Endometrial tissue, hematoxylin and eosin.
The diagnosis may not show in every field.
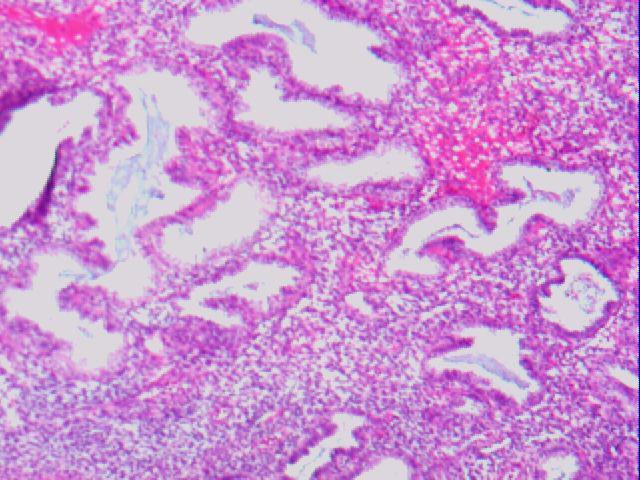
Diagnosis: secretory-phase endometrium.